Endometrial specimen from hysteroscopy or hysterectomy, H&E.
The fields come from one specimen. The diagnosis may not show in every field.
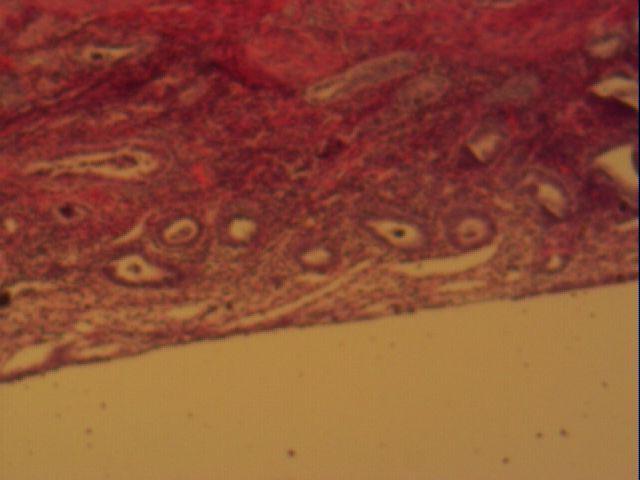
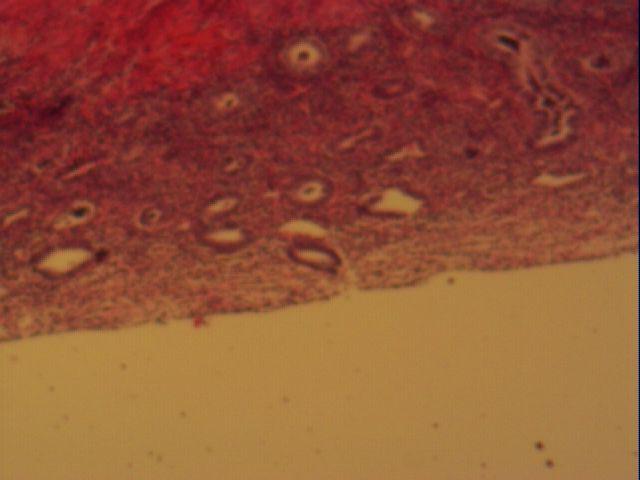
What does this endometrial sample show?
Proliferative-phase endometrium.